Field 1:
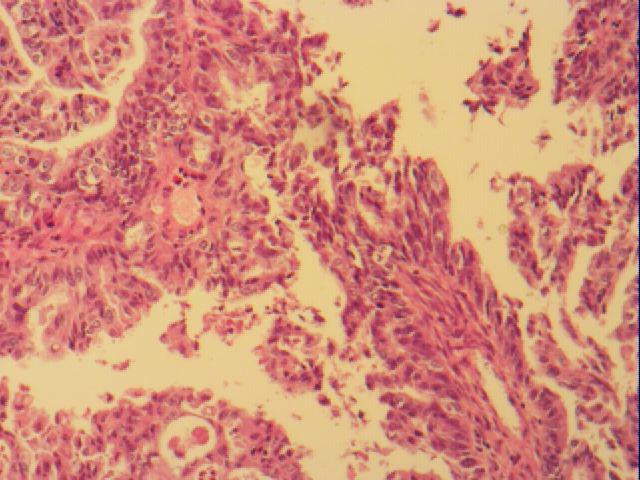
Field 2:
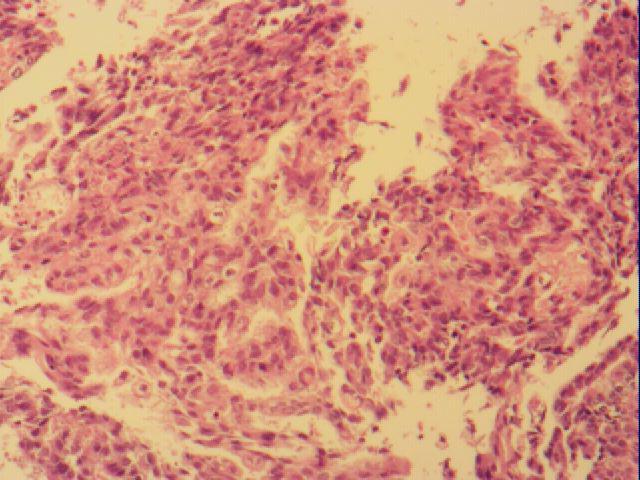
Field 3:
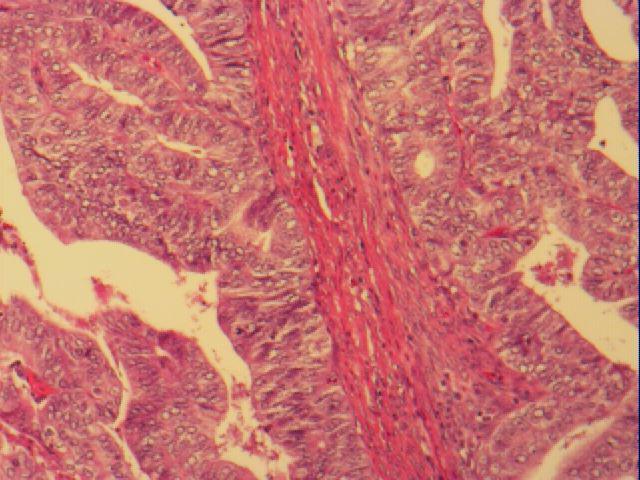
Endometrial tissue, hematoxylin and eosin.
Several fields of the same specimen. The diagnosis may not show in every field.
The findings are those of adenocarcinoma of the endometrium.